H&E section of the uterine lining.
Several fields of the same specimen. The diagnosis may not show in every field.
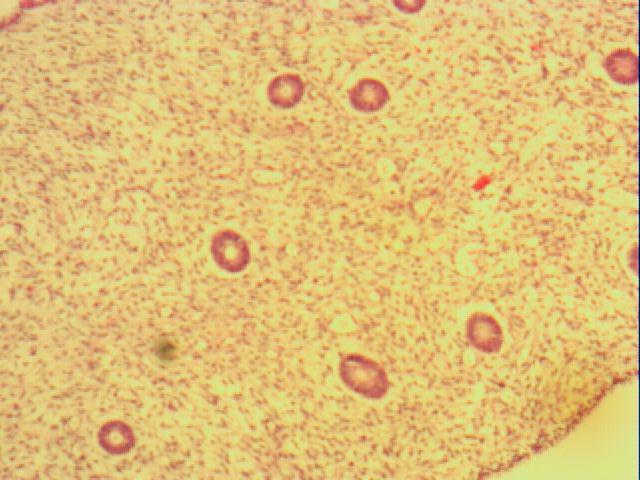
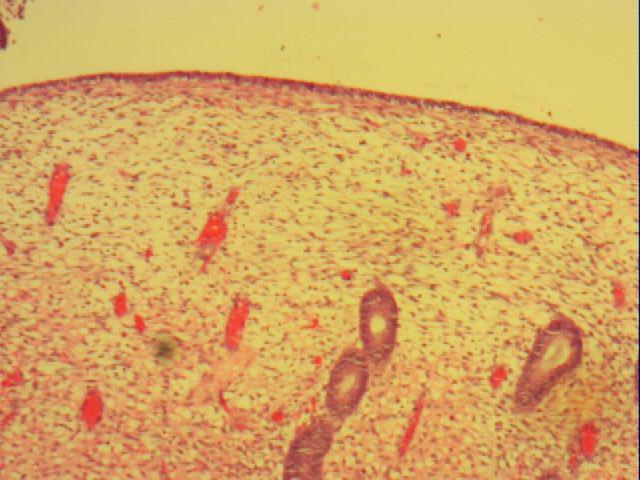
Impression: endometrial polyp.